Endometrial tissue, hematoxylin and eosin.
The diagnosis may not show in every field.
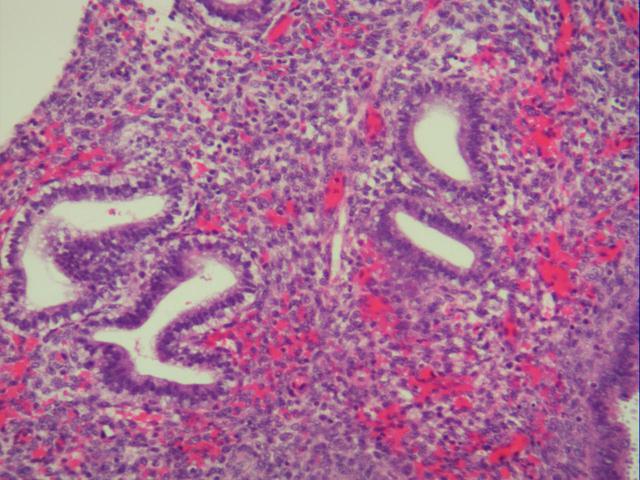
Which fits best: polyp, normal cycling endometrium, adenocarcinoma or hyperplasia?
Normal cycling endometrium.
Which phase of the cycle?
Secretory.